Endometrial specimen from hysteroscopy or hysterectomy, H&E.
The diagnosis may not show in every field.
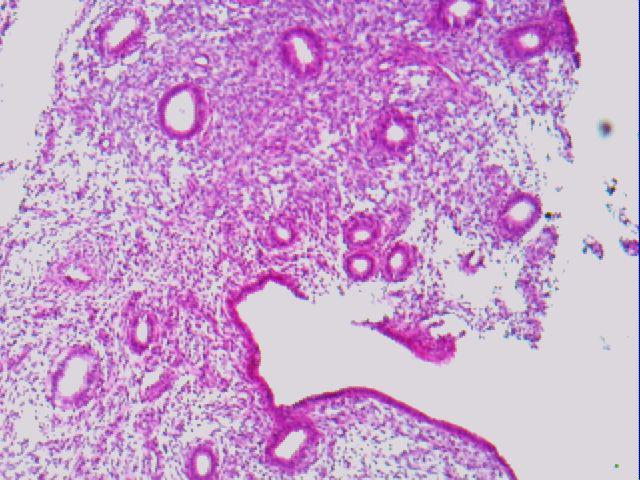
Impression: normal endometrium, proliferative (follicular) phase.